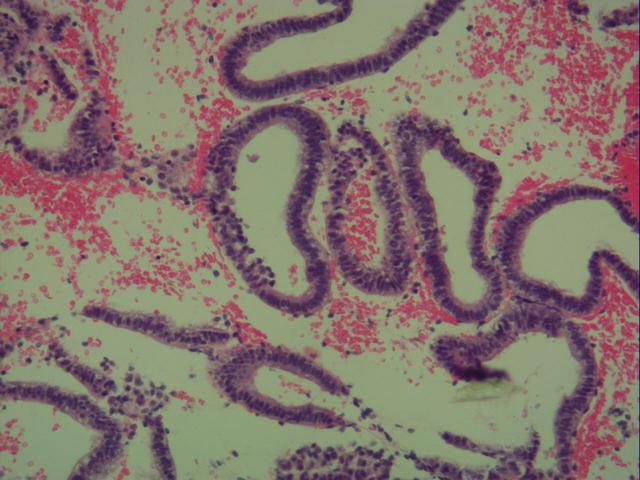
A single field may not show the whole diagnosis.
Endometrial tissue, hematoxylin and eosin.
Appearances are of normal secretory endometrium.